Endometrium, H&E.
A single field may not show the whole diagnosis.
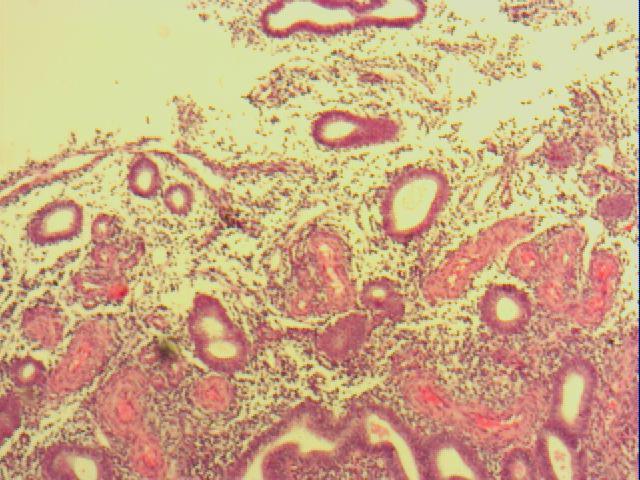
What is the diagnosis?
Normal endometrium, proliferative (follicular) phase.